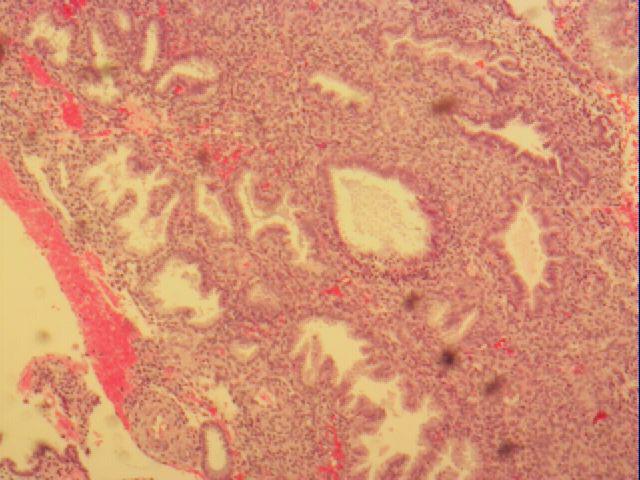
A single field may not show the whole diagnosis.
Endometrial tissue, hematoxylin and eosin.
The findings are those of normal secretory endometrium.